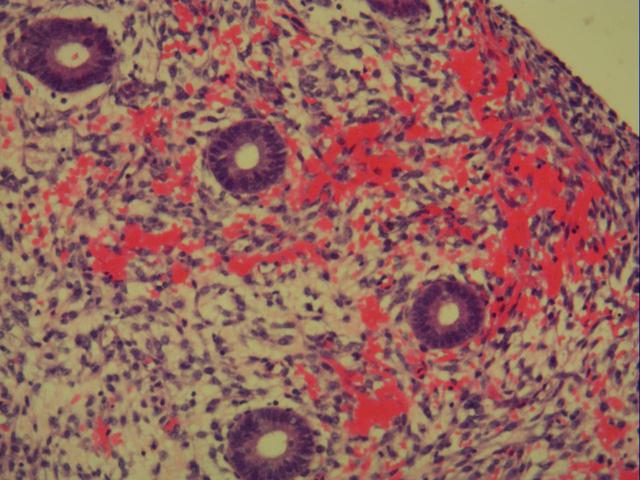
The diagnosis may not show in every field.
Endometrium, H&E.
The tissue shows proliferative-phase endometrium.